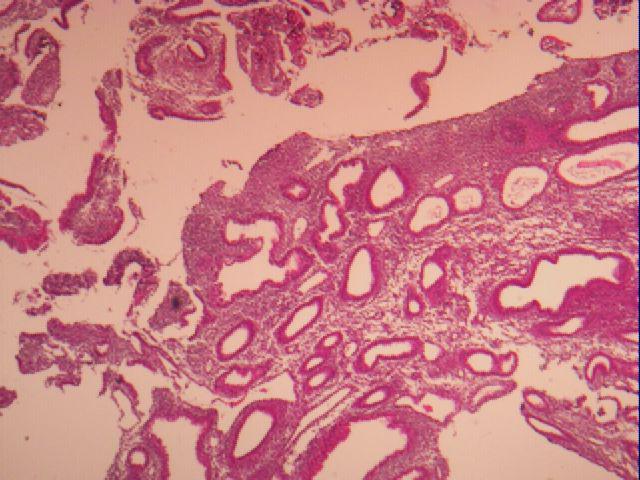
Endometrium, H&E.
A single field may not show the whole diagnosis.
The findings are those of simple endometrial hyperplasia without atypia.